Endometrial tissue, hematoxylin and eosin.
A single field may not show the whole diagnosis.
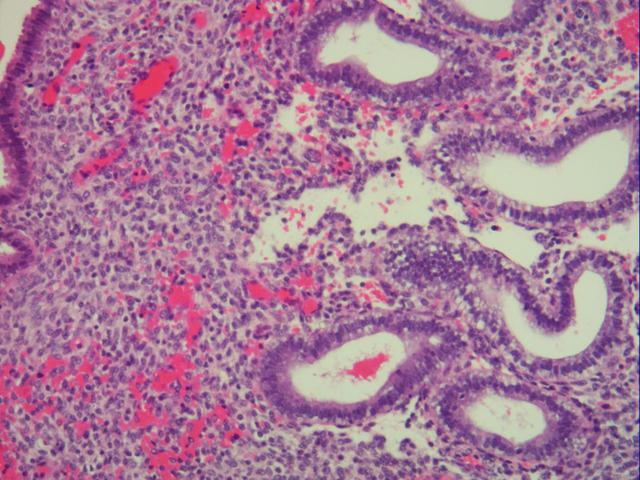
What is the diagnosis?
Secretory-phase endometrium.